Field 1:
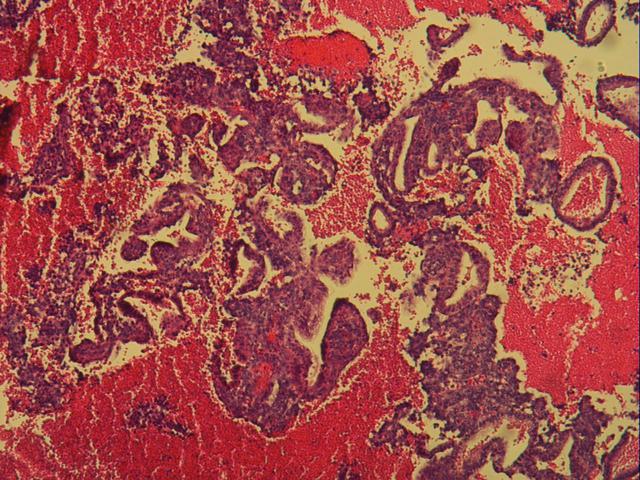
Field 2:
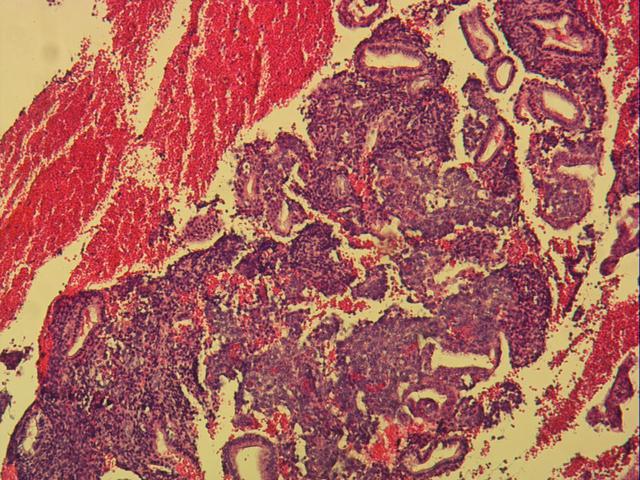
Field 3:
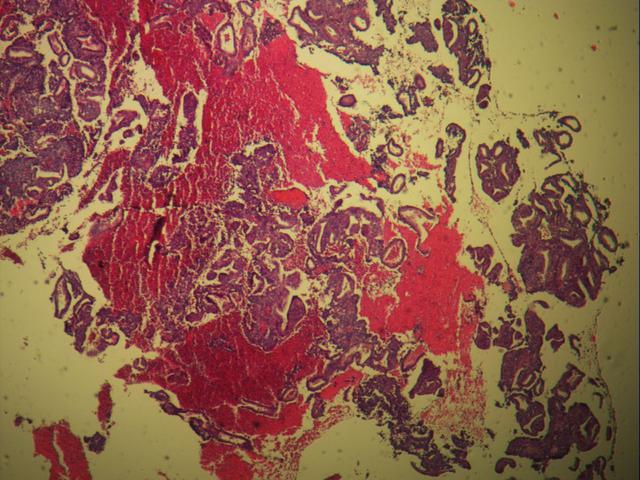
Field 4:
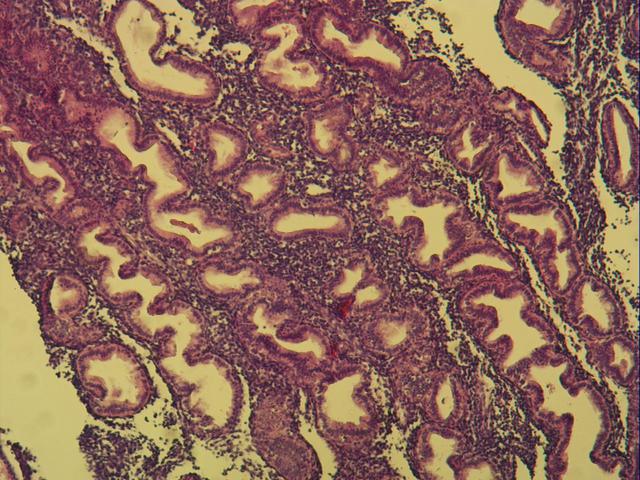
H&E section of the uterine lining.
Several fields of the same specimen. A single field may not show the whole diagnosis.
Appearances are of normal endometrium, menstrual phase.